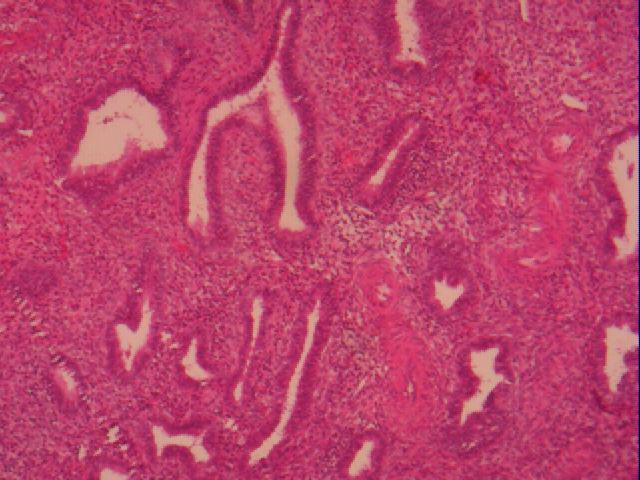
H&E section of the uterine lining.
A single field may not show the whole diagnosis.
Appearances are of an endometrial polyp.